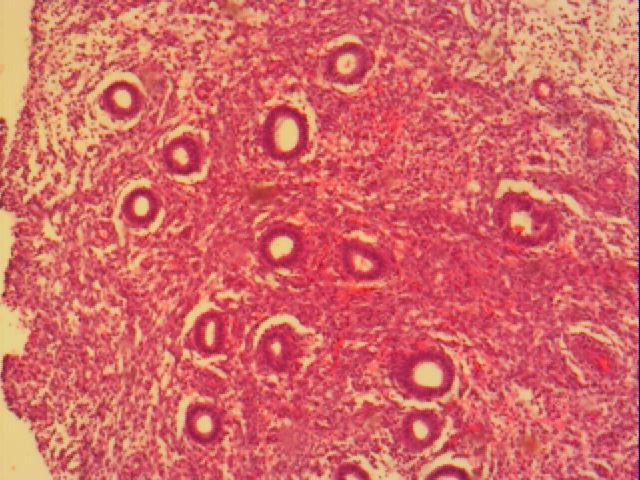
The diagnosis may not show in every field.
Endometrium, H&E.
Diagnosis: proliferative-phase endometrium.